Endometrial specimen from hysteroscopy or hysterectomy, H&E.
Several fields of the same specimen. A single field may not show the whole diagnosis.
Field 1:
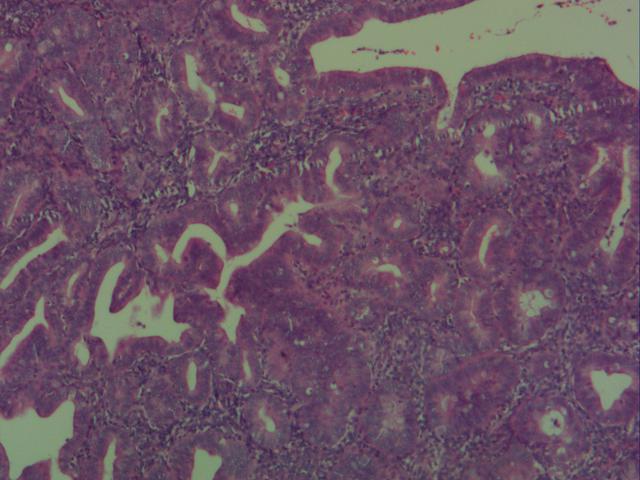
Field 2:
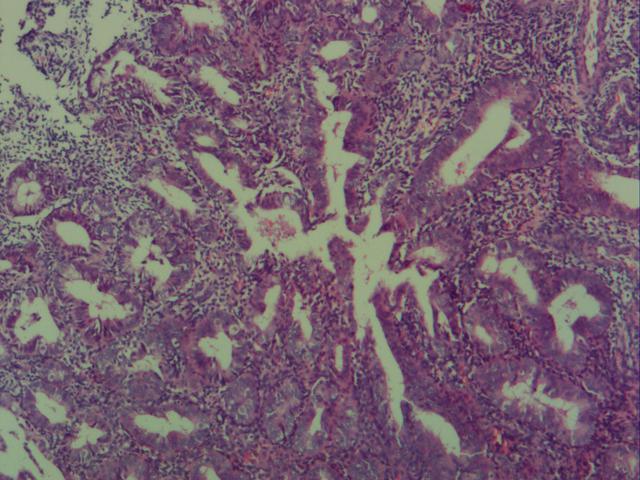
Appearances are of complex endometrial hyperplasia.